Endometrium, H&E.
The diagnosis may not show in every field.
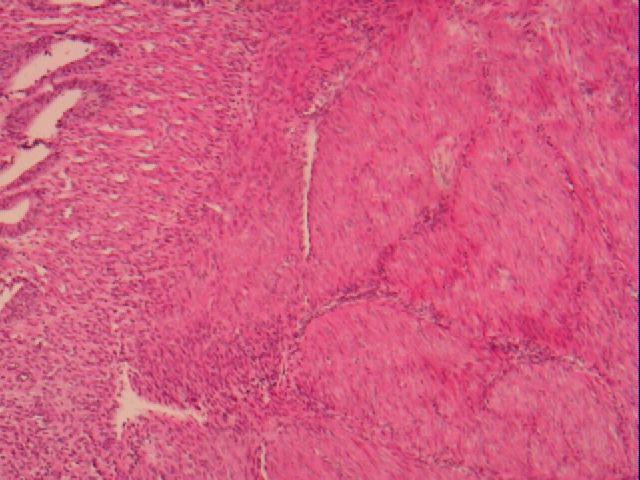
Diagnosis: benign endometrial polyp.